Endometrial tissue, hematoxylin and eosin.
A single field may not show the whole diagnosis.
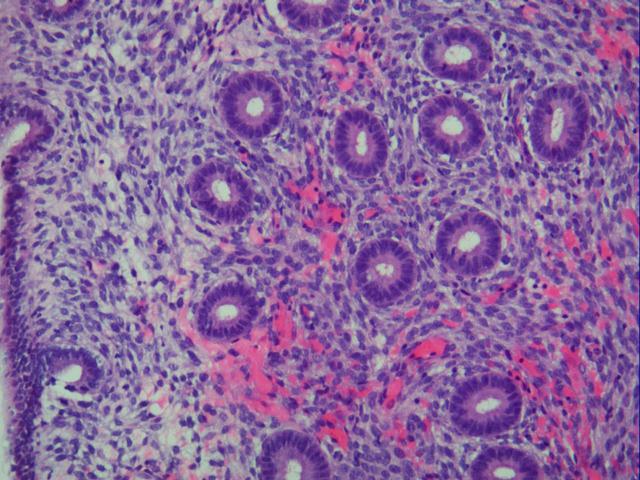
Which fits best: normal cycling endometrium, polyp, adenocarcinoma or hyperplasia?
Normal cycling endometrium.
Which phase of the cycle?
Proliferative.